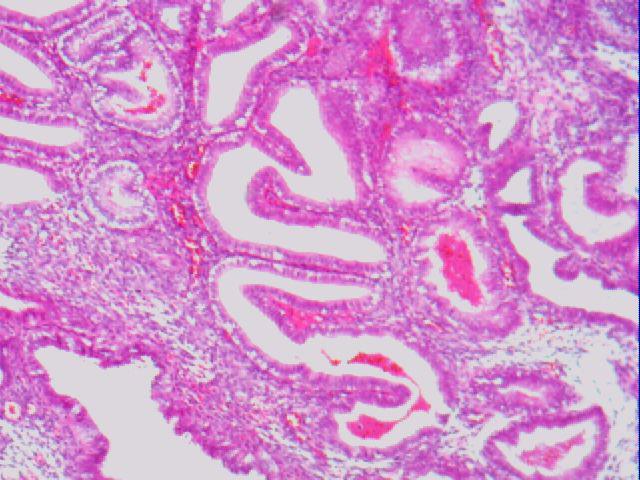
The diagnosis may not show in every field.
H&E section of the uterine lining.
Diagnosis: normal endometrium, secretory (luteal) phase.